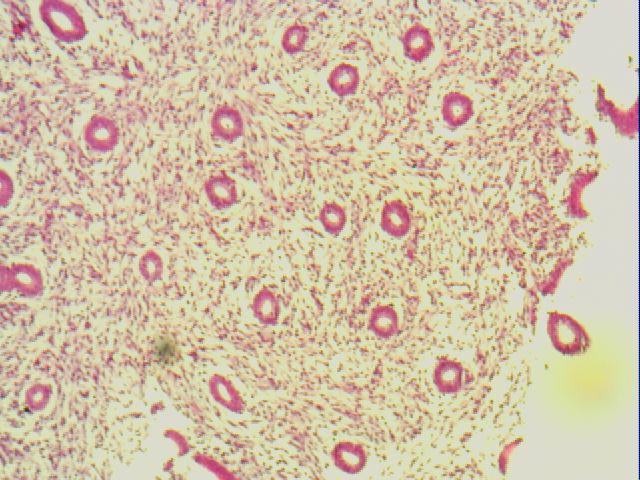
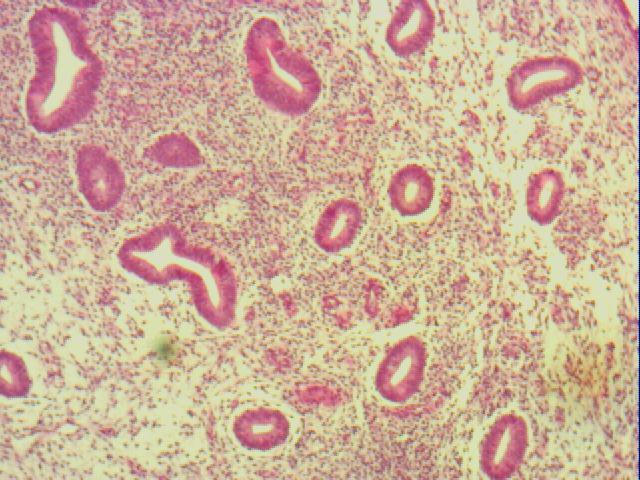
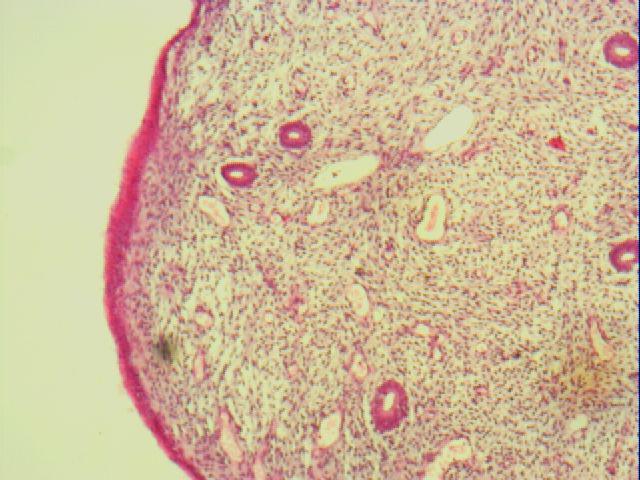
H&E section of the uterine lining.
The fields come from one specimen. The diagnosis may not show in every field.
The findings are those of a benign endometrial polyp.